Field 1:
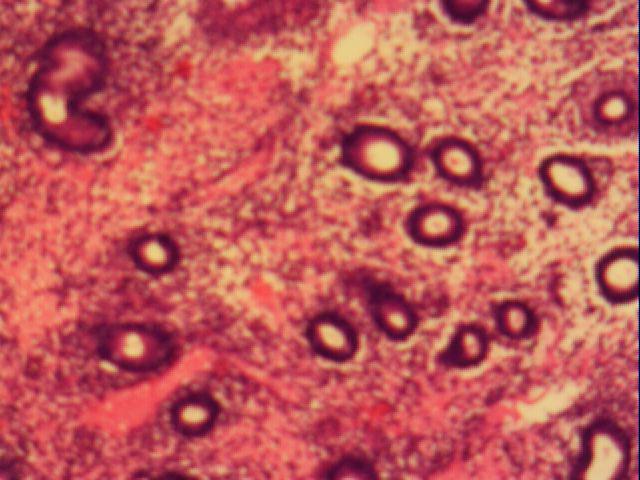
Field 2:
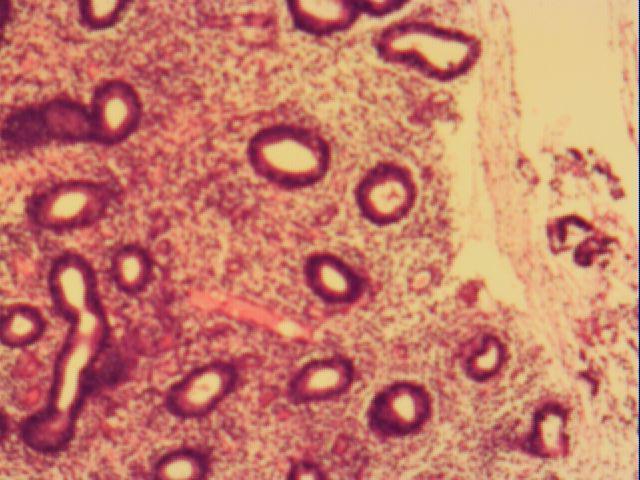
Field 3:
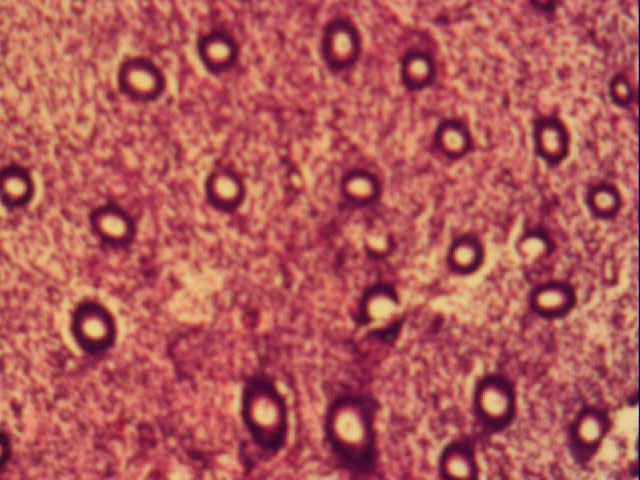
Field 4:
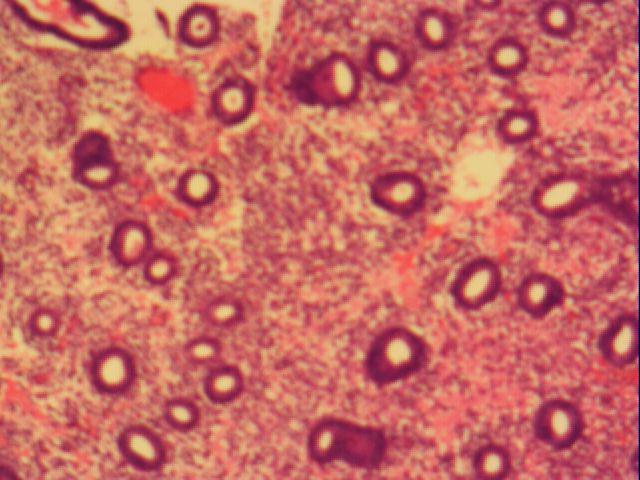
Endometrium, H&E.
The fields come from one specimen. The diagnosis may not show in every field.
Diagnosis: normal proliferative endometrium.